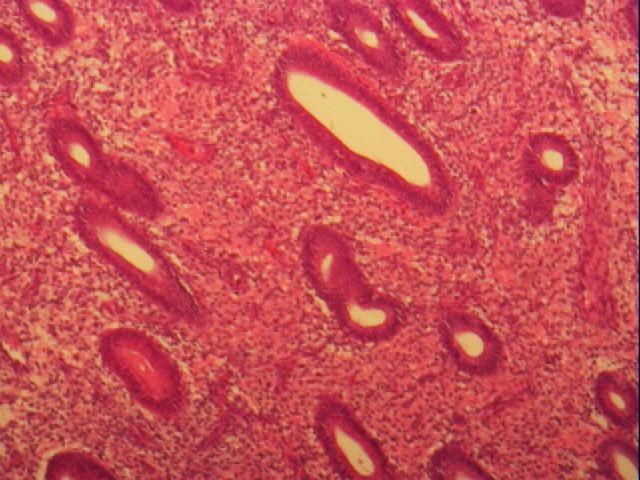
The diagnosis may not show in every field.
Endometrial tissue, hematoxylin and eosin.
Diagnosis: normal endometrium, proliferative (follicular) phase.